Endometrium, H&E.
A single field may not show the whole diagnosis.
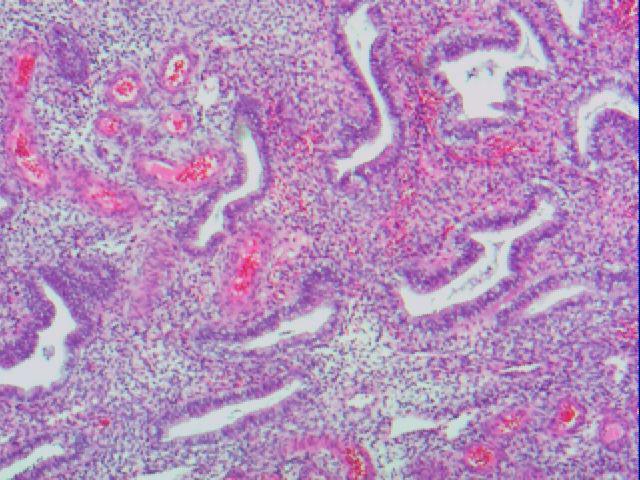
The tissue shows an endometrial polyp.